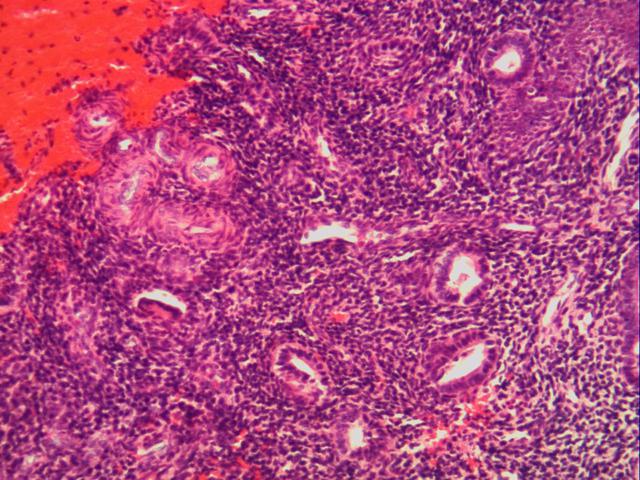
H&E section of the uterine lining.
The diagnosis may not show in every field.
The findings are those of a benign endometrial polyp.